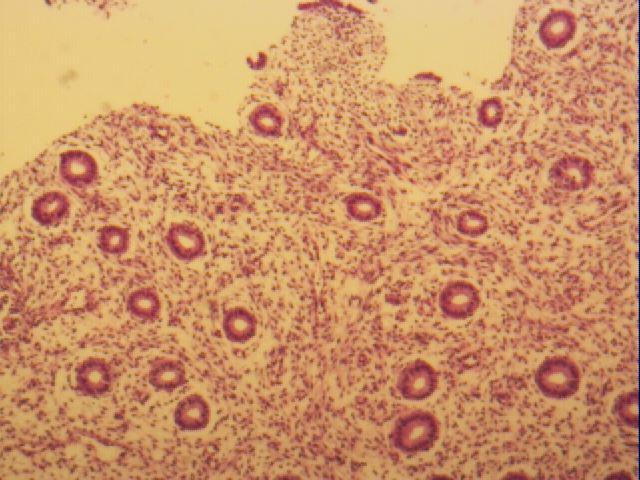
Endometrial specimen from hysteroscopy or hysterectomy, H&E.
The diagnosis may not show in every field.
Diagnosis: normal proliferative endometrium.